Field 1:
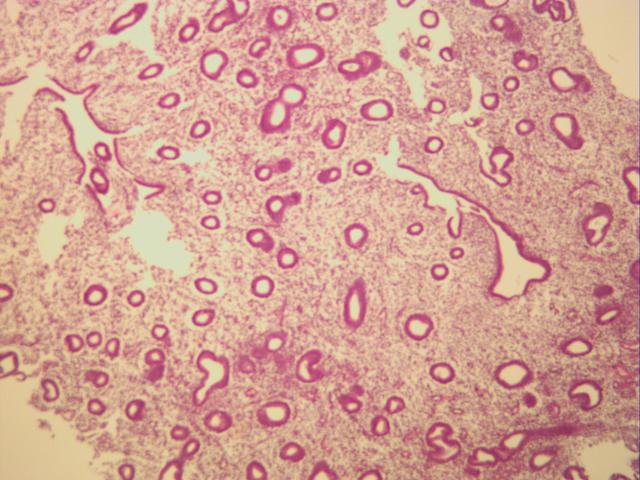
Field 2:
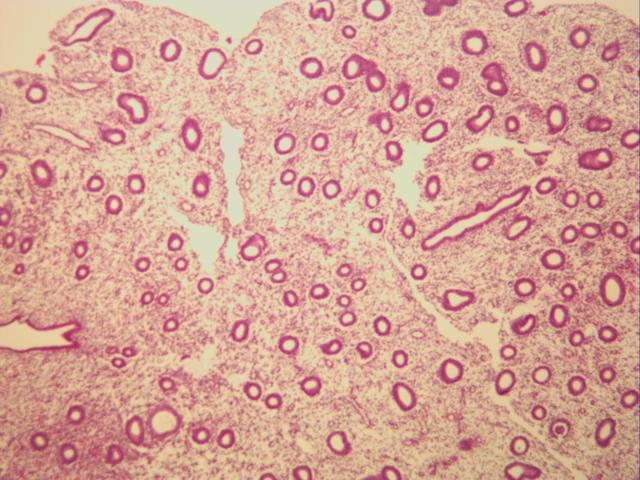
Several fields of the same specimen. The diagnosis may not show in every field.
H&E section of the uterine lining.
The findings are those of normal endometrium, proliferative (follicular) phase.